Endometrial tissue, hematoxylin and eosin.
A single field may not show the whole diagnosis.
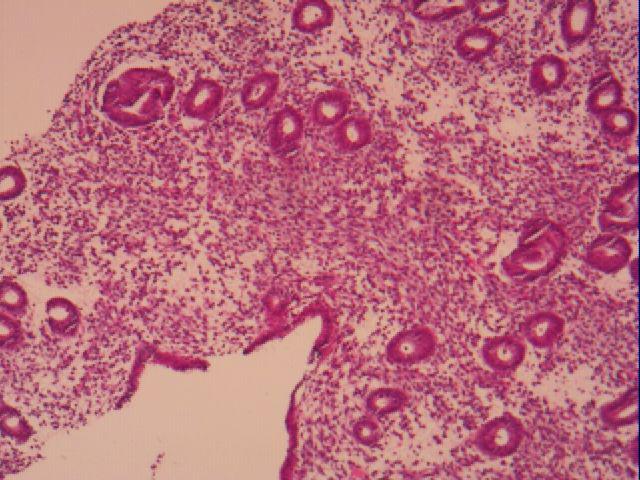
Diagnosis: benign endometrial polyp.